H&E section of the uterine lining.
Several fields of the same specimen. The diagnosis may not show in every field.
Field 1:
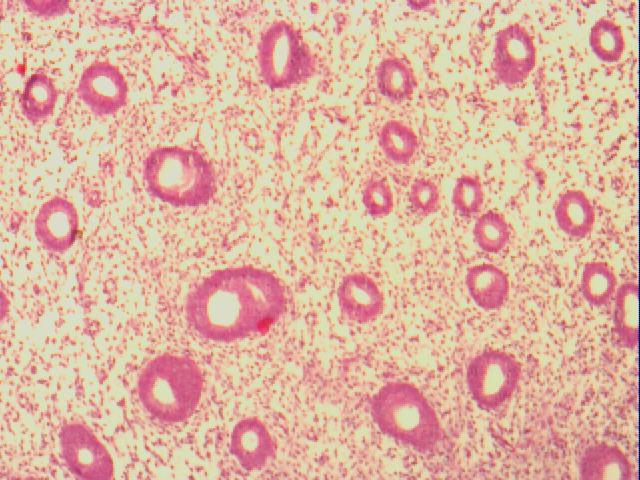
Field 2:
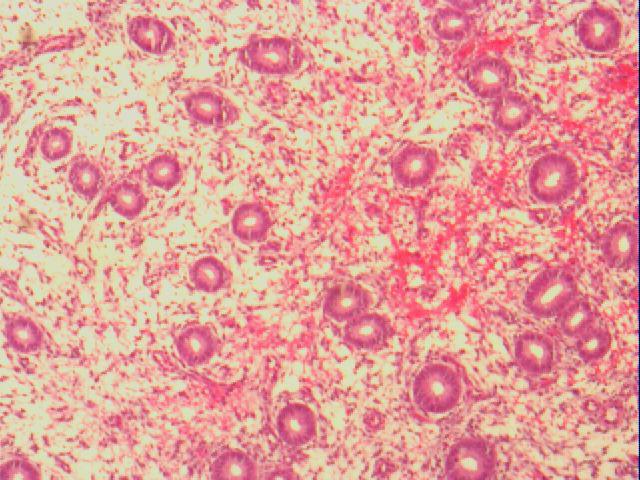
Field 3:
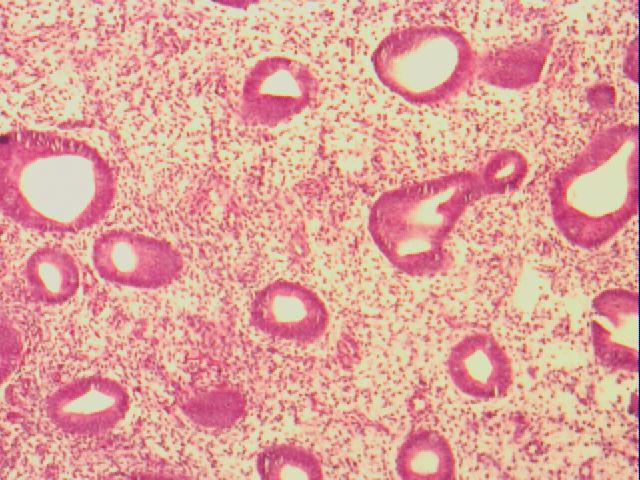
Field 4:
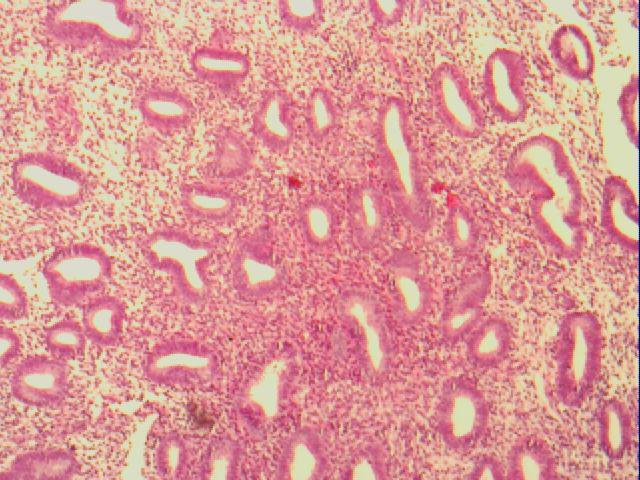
The tissue shows normal proliferative endometrium.